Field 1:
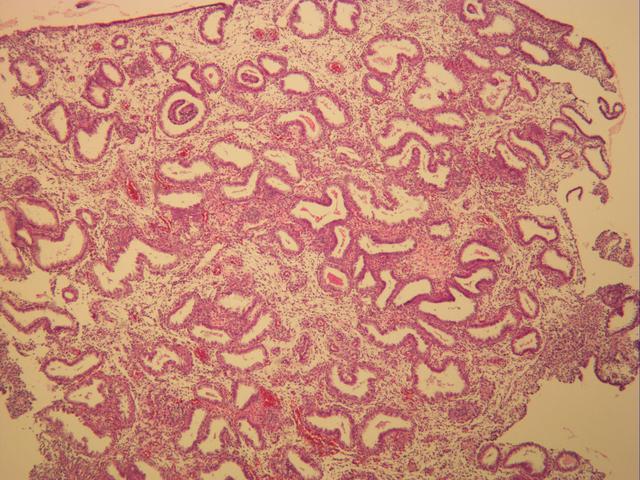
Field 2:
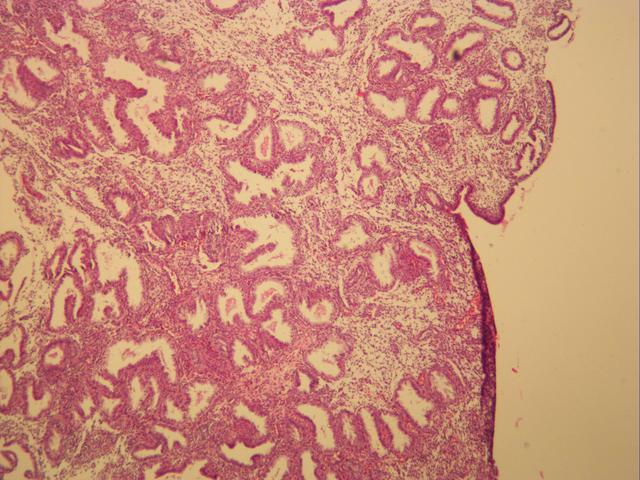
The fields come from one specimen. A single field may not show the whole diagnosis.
Endometrium, H&E.
Diagnosis: normal secretory endometrium.